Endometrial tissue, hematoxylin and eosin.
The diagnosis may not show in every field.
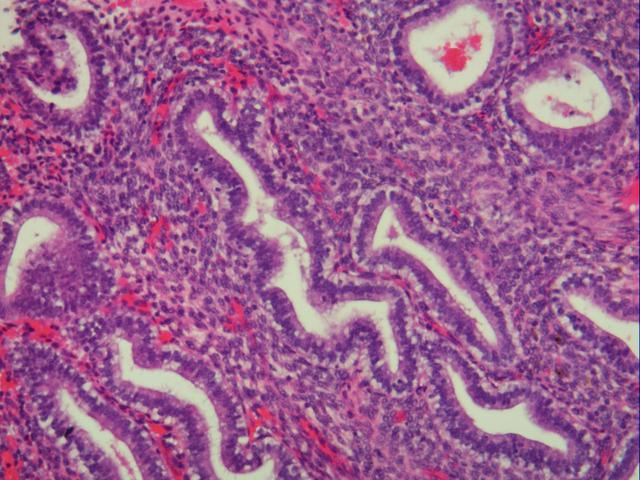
Diagnosis: secretory-phase endometrium.